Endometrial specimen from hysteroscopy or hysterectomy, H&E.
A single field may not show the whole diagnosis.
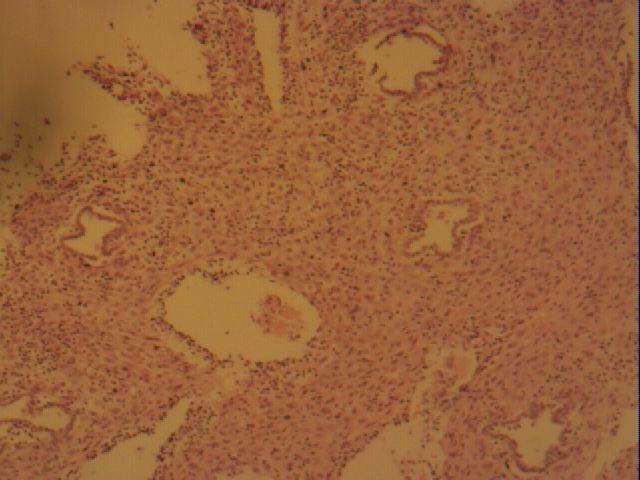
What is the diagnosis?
Normal secretory endometrium.